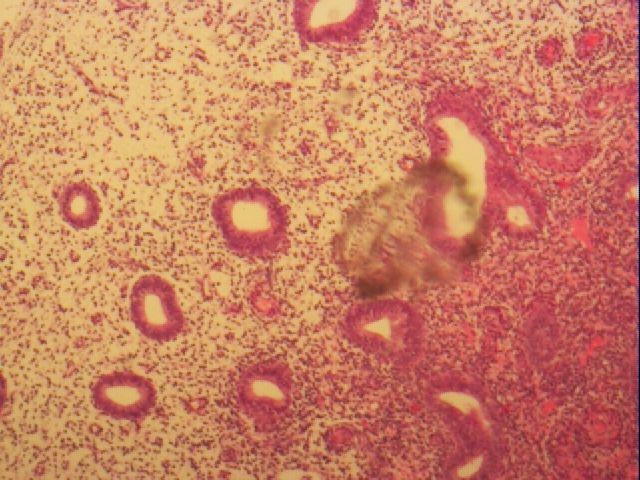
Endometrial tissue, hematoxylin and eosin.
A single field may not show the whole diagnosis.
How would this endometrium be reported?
Normal proliferative endometrium.